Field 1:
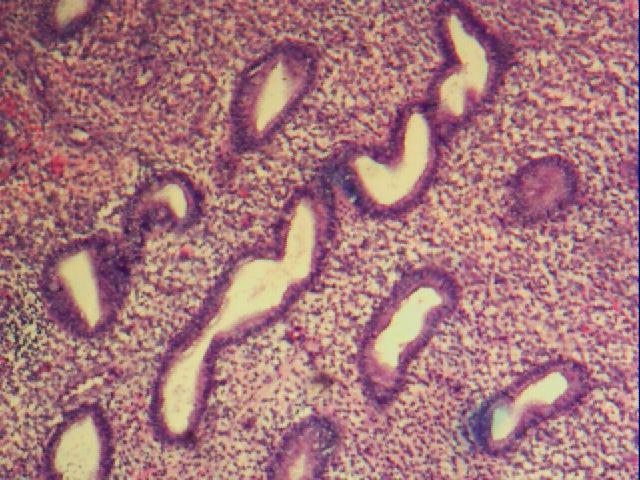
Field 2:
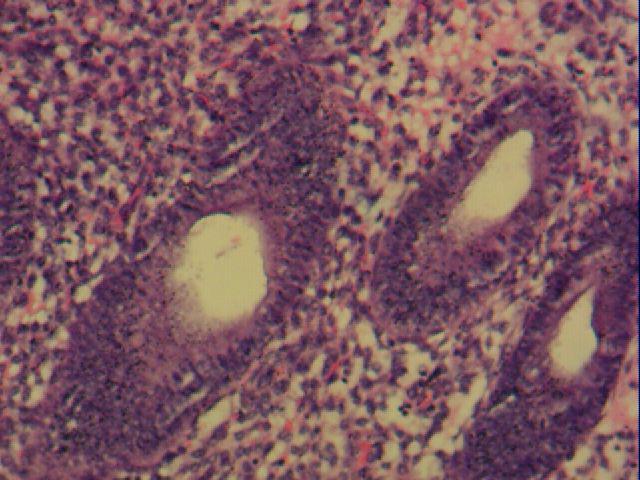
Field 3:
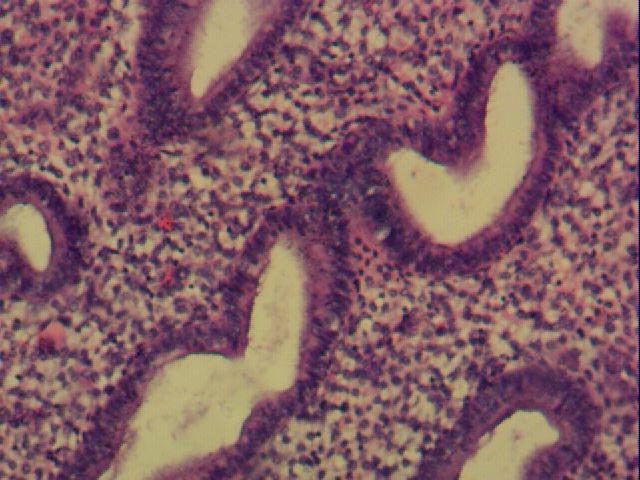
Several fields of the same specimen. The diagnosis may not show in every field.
H&E section of the uterine lining.
Diagnosis: normal endometrium, proliferative (follicular) phase.